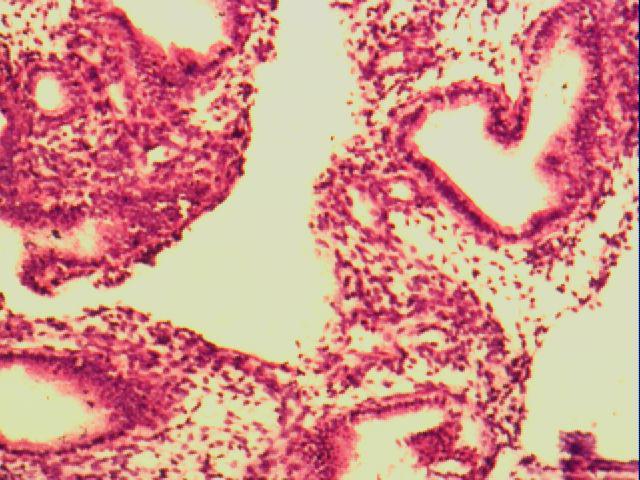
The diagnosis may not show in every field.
Endometrial specimen from hysteroscopy or hysterectomy, H&E.
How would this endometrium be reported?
Normal secretory endometrium.